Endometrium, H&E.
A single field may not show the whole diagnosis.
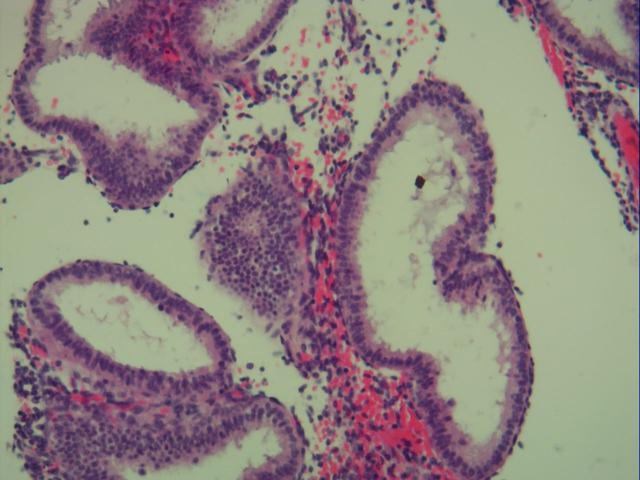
The tissue shows normal endometrium, secretory (luteal) phase.